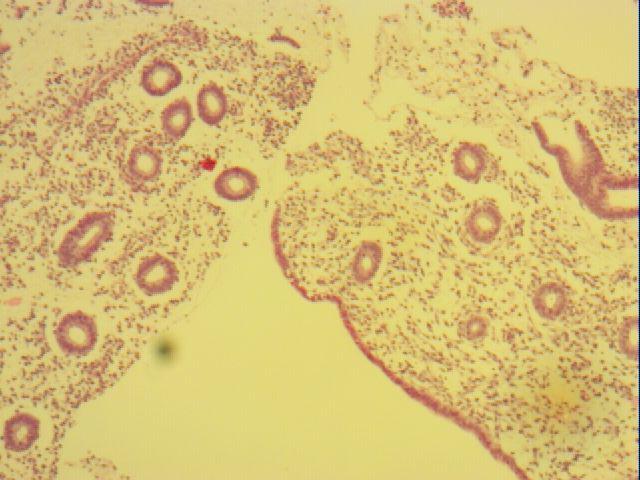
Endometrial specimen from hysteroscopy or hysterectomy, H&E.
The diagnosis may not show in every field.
The findings are those of an endometrial polyp.